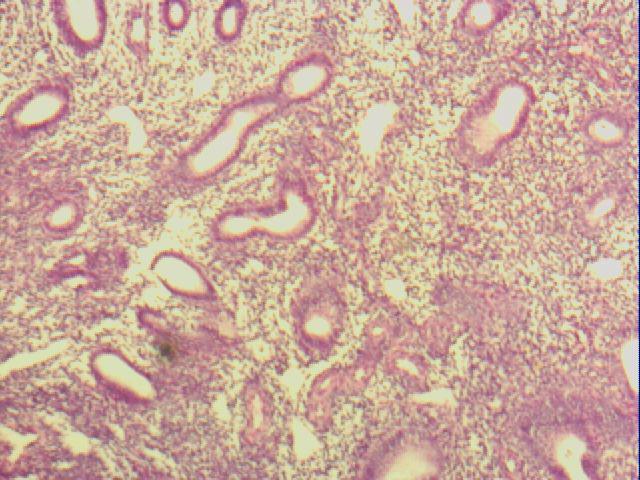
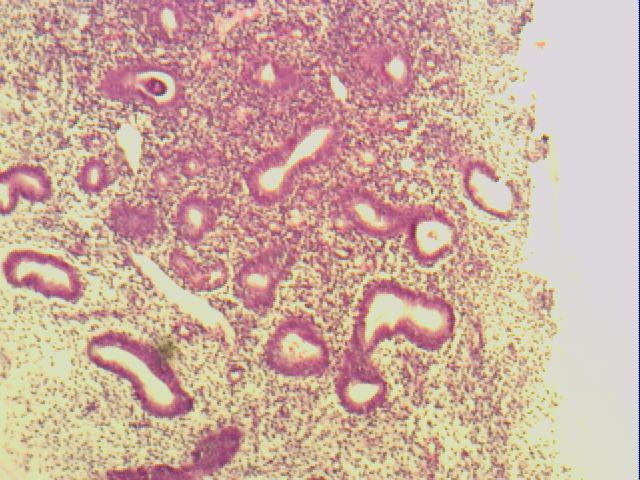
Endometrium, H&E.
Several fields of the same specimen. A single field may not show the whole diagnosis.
Appearances are of normal endometrium, proliferative (follicular) phase.